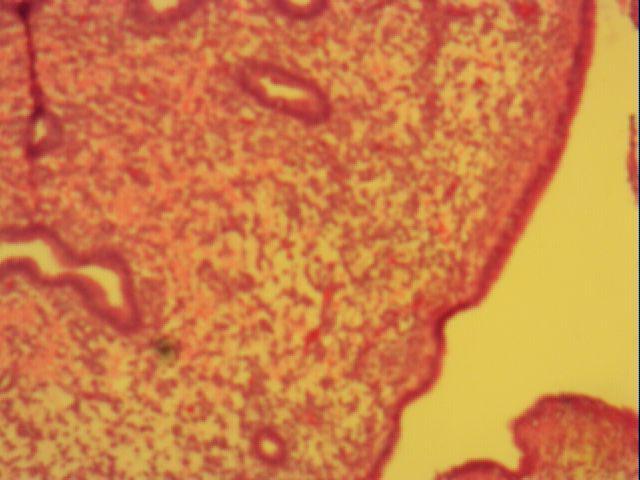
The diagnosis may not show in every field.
Endometrial specimen from hysteroscopy or hysterectomy, H&E.
Appearances are of an endometrial polyp.